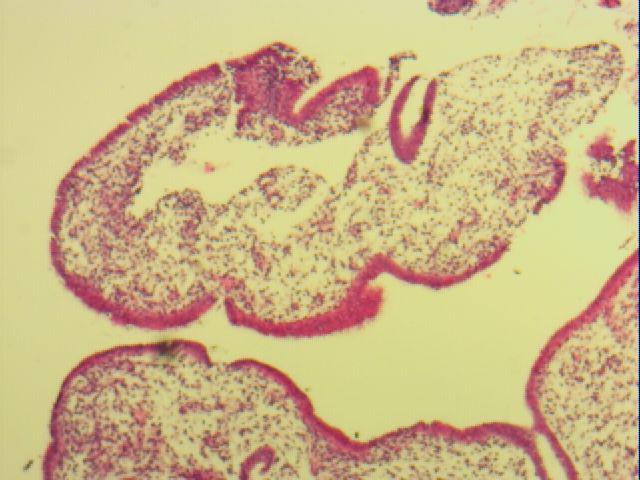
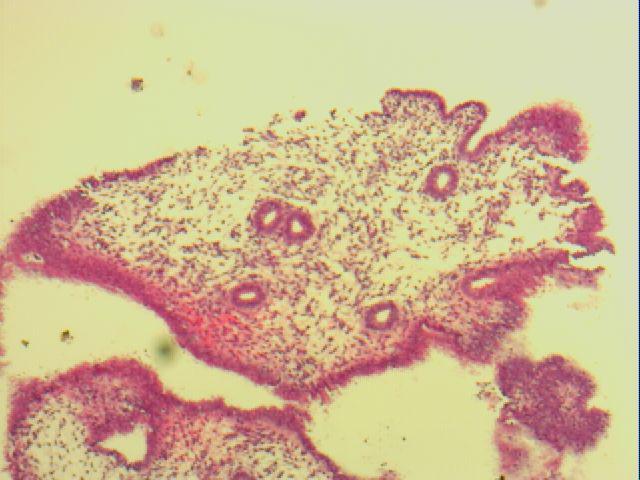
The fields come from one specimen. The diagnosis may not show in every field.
Endometrial tissue, hematoxylin and eosin.
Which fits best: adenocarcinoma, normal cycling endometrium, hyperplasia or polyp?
Normal cycling endometrium.
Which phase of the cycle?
Proliferative.